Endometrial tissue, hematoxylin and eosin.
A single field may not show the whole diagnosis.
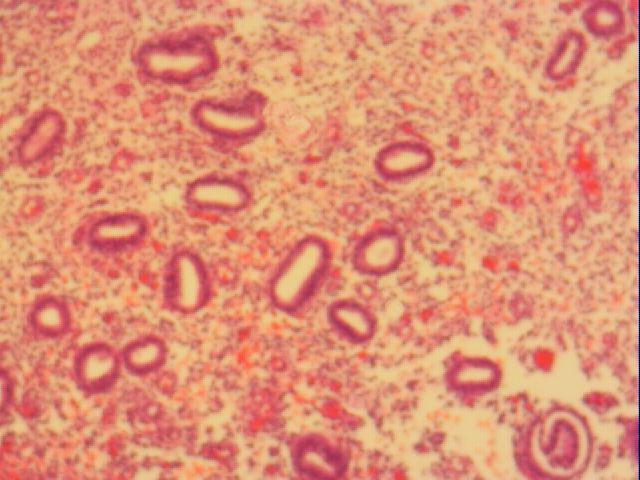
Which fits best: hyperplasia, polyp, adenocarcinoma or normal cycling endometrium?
Normal cycling endometrium.
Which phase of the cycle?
Proliferative.